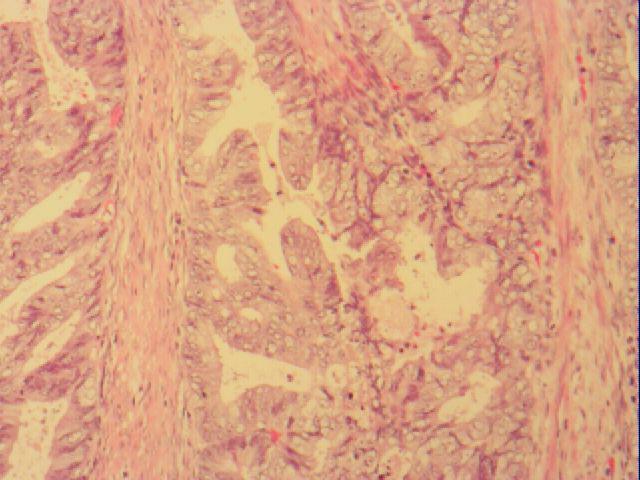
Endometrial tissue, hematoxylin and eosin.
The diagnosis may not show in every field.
The tissue shows adenocarcinoma of the endometrium.